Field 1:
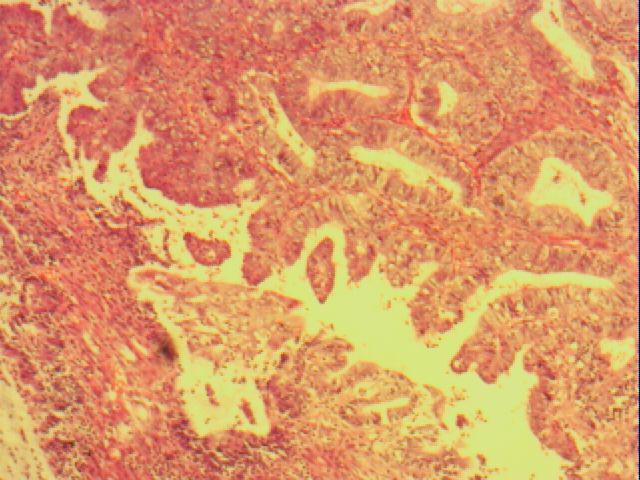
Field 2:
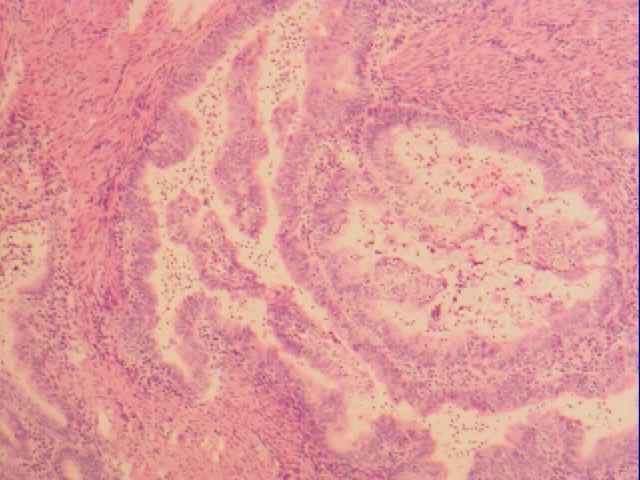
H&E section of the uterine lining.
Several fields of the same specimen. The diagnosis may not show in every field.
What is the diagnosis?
Adenocarcinoma of the endometrium.